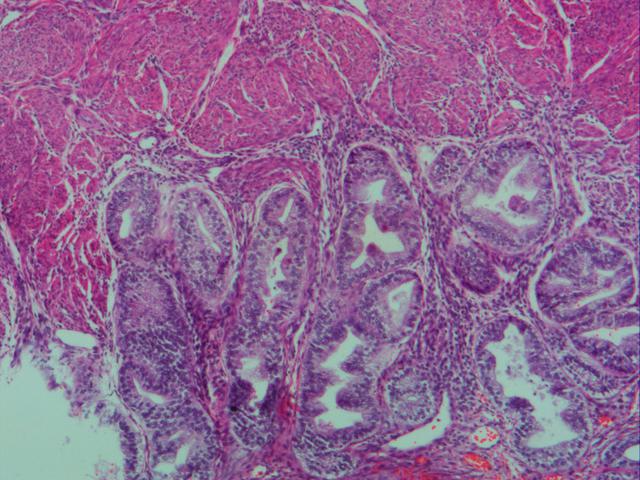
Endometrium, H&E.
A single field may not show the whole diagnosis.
Impression: endometrial adenocarcinoma.